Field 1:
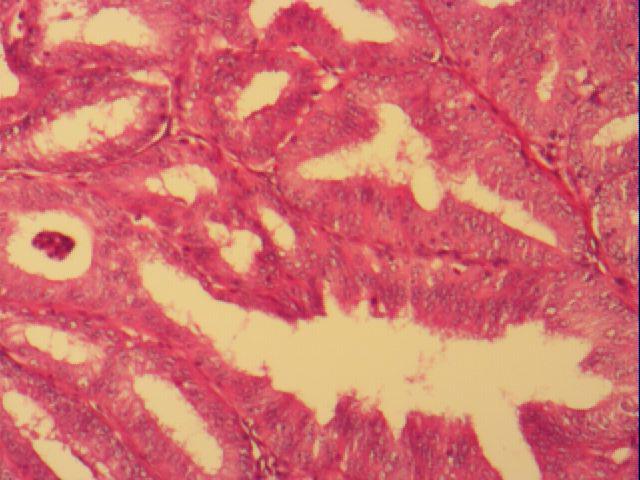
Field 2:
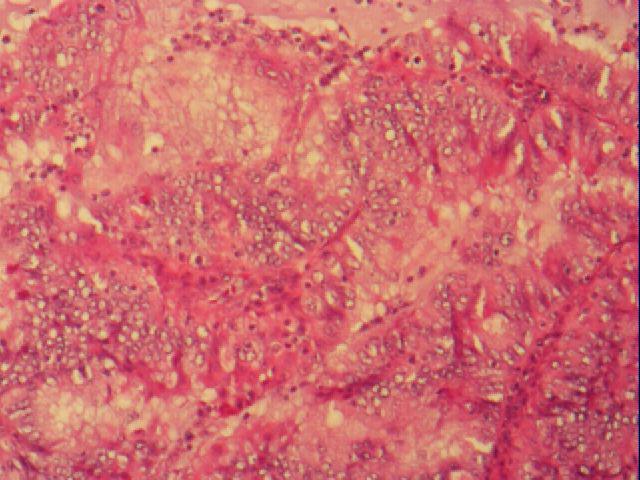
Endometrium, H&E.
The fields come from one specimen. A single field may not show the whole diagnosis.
Diagnosis: adenocarcinoma of the endometrium.